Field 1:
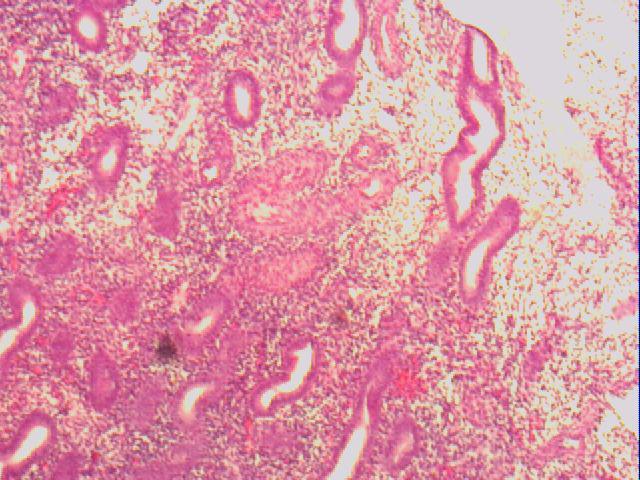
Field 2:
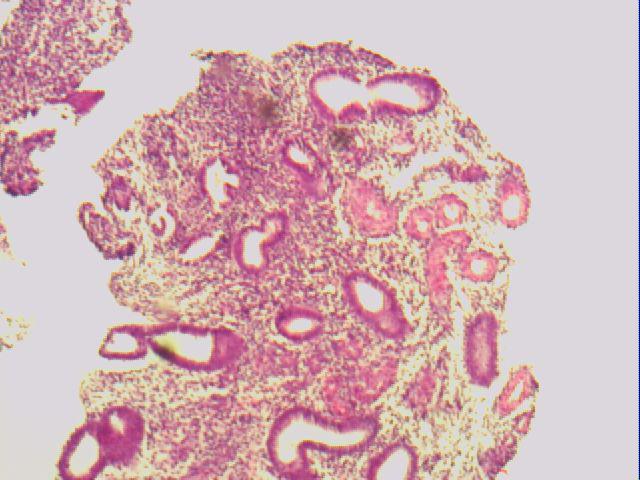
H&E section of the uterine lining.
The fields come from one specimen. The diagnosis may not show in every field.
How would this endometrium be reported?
Normal proliferative endometrium.